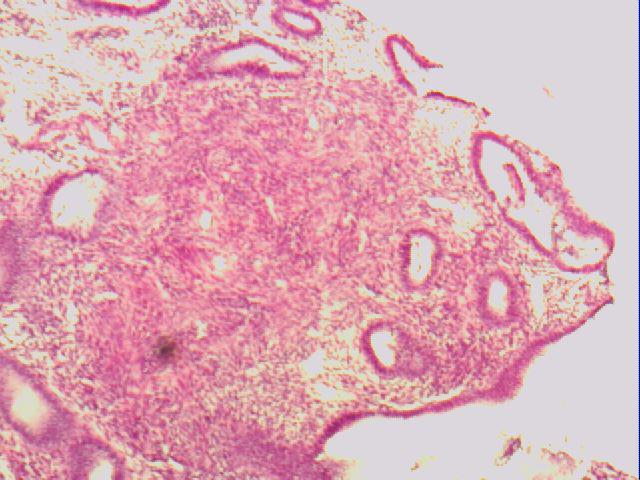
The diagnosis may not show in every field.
H&E section of the uterine lining.
Diagnosis: normal endometrium, proliferative (follicular) phase.